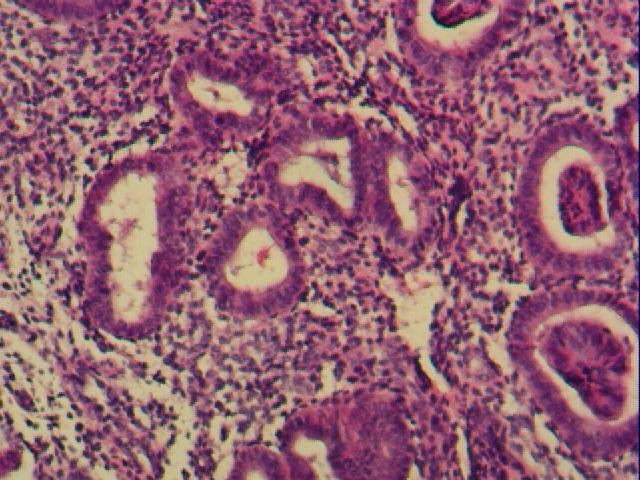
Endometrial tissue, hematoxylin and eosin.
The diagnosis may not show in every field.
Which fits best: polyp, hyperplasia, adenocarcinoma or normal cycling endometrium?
Normal cycling endometrium.
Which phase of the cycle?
Proliferative.